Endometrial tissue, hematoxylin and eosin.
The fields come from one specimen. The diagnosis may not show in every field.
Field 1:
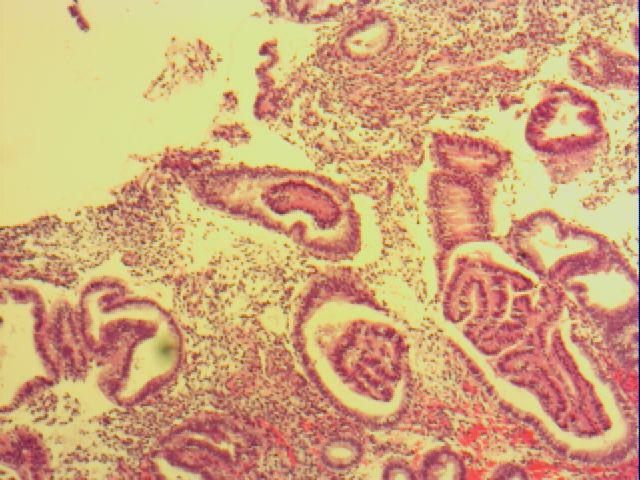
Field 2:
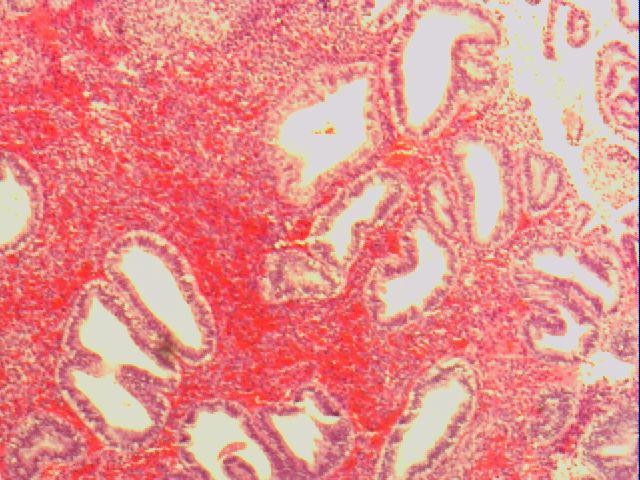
Impression: secretory-phase endometrium.